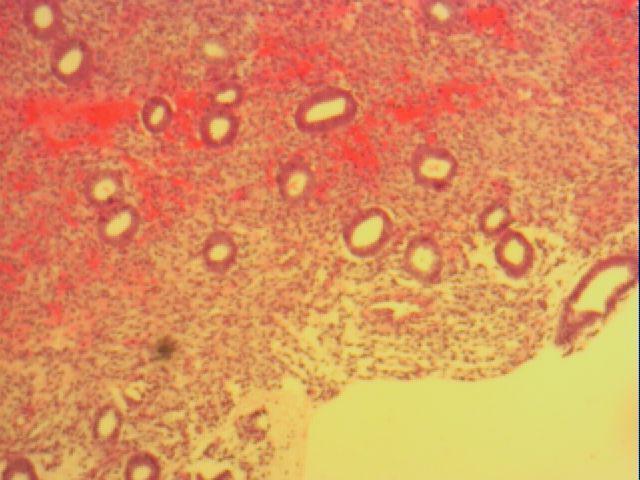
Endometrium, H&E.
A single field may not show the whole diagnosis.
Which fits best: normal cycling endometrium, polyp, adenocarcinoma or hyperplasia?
Polyp.